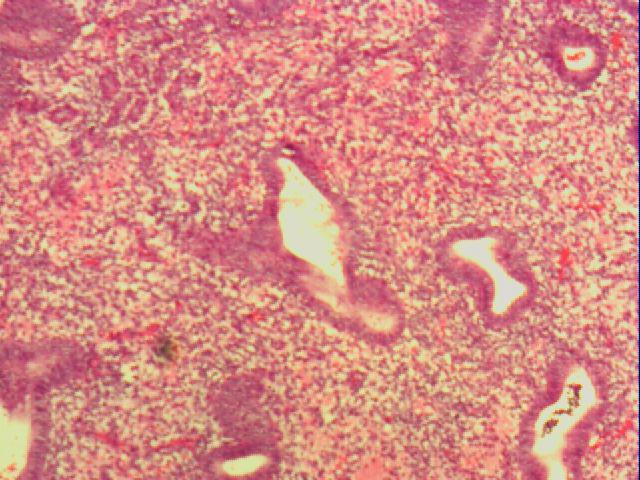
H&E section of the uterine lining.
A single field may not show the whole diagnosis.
The findings are those of a benign endometrial polyp.